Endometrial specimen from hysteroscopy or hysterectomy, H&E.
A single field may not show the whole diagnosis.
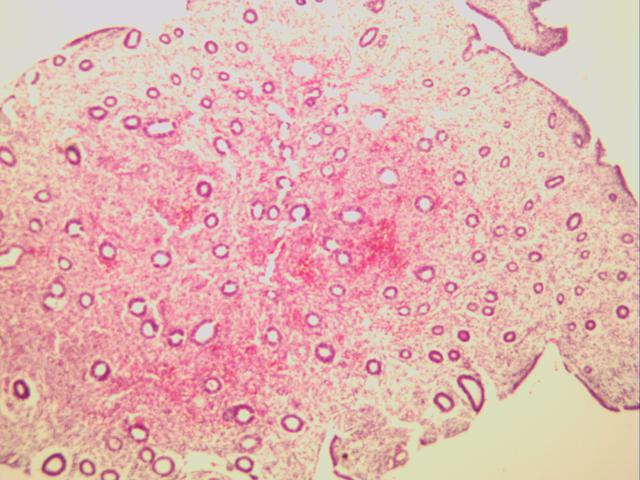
Impression: proliferative-phase endometrium.